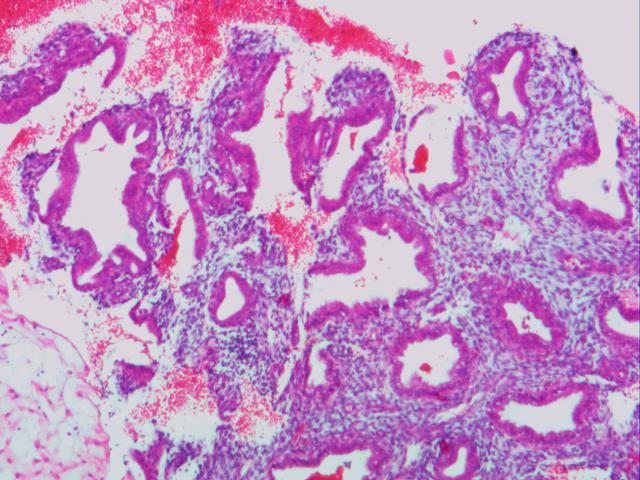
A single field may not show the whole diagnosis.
H&E section of the uterine lining.
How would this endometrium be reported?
Secretory-phase endometrium.